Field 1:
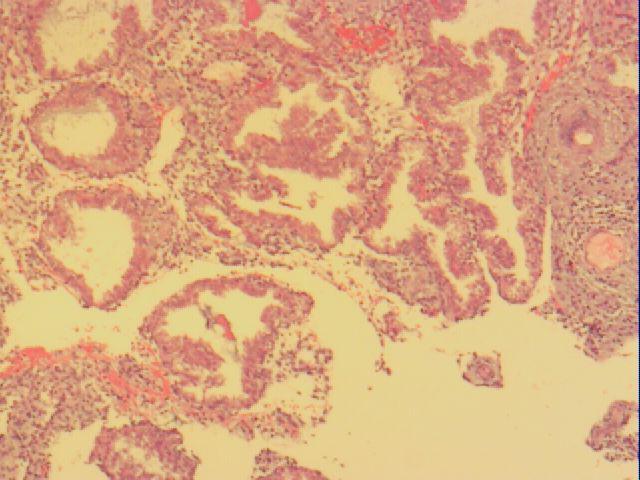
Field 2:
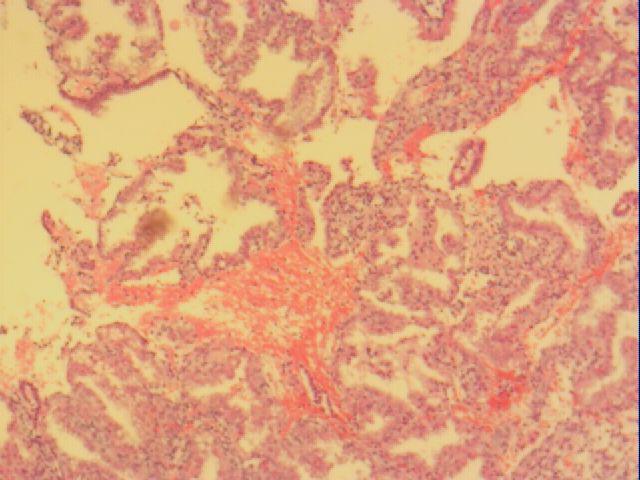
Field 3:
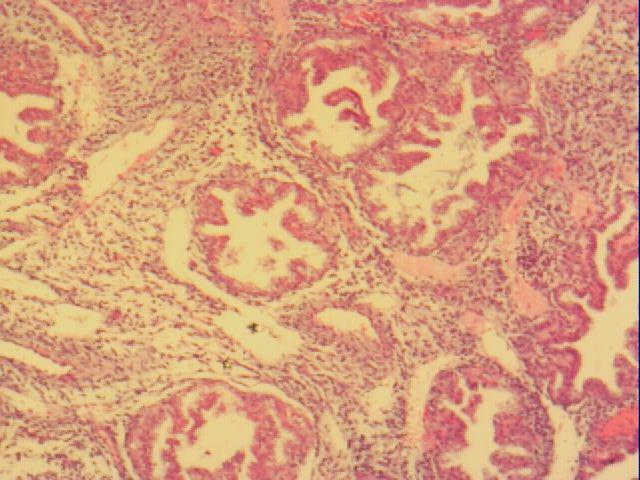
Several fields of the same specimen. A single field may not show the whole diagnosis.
Endometrial specimen from hysteroscopy or hysterectomy, H&E.
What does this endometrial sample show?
Normal endometrium, secretory (luteal) phase.